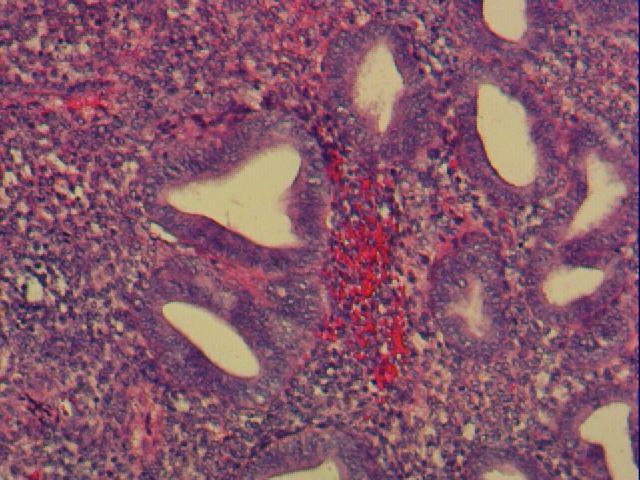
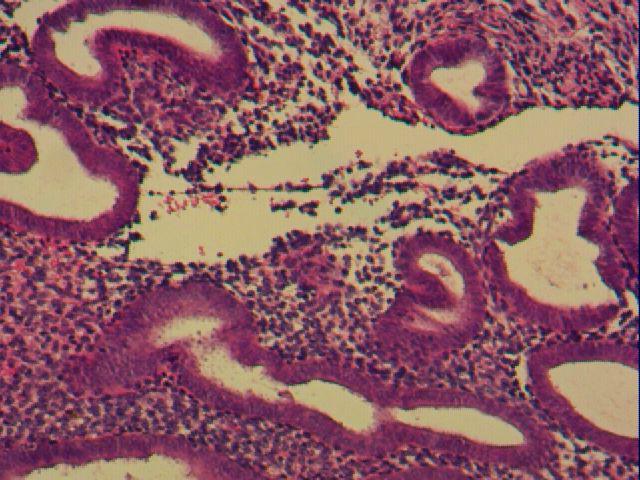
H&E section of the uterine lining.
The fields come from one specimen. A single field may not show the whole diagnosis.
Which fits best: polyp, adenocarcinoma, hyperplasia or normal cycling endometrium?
Normal cycling endometrium.
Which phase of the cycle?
Proliferative.